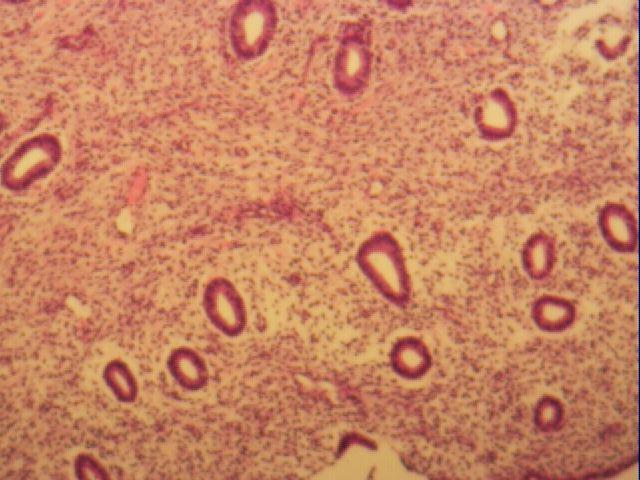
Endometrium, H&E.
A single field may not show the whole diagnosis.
The findings are those of normal proliferative endometrium.